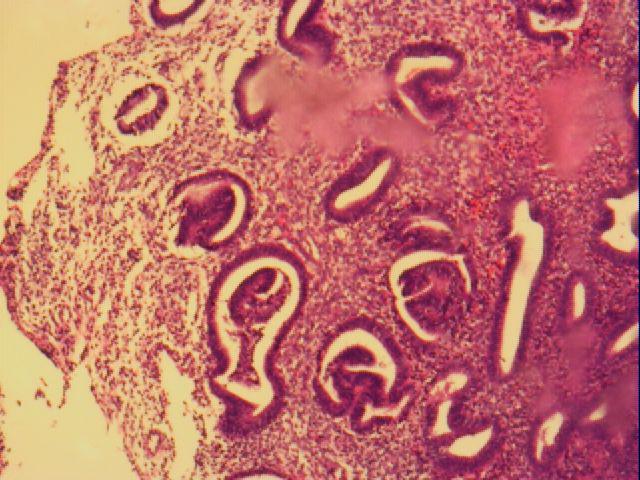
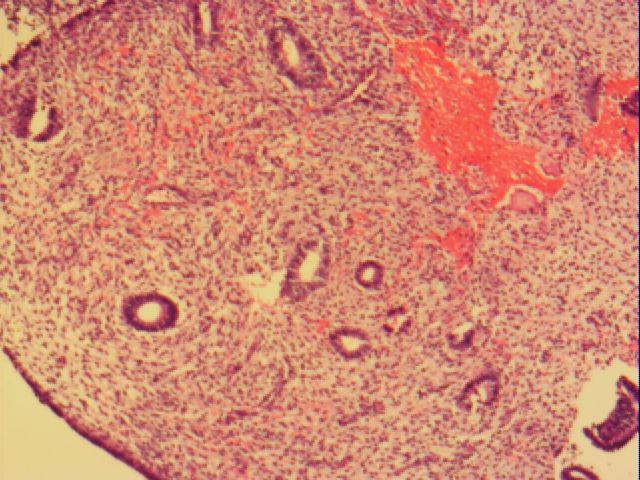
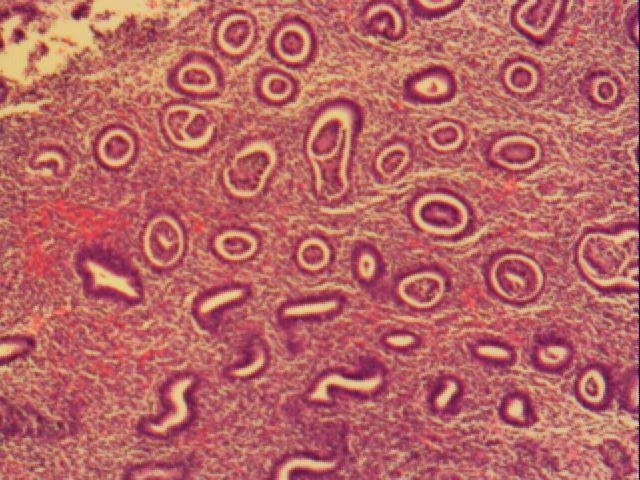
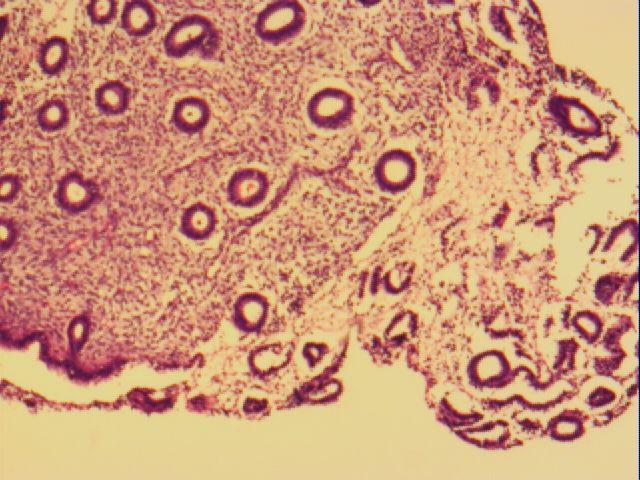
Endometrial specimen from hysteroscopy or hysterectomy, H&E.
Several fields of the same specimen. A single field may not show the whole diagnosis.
Appearances are of an endometrial polyp.